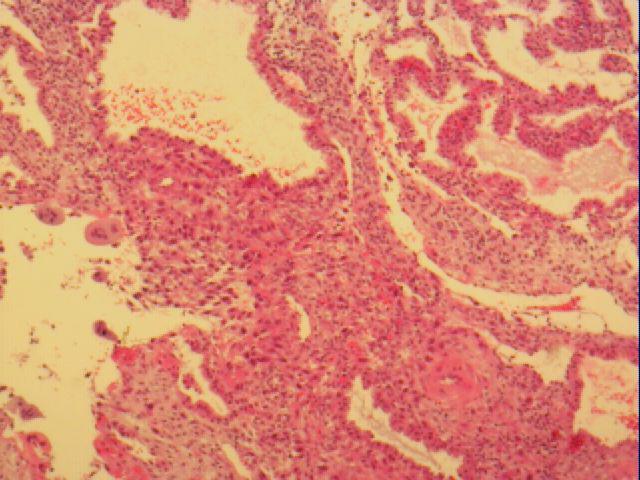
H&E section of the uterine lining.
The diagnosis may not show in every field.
The tissue shows normal secretory endometrium.